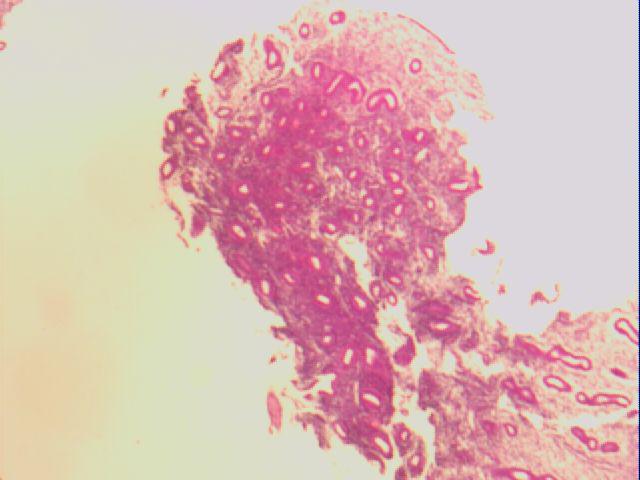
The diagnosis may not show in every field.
Endometrium, H&E.
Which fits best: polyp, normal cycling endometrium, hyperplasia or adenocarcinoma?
Polyp.